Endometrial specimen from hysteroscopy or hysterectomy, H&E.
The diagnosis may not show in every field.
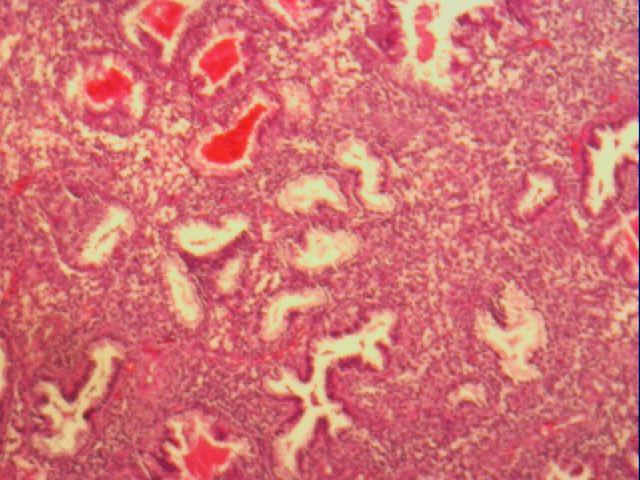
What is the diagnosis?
Normal secretory endometrium.